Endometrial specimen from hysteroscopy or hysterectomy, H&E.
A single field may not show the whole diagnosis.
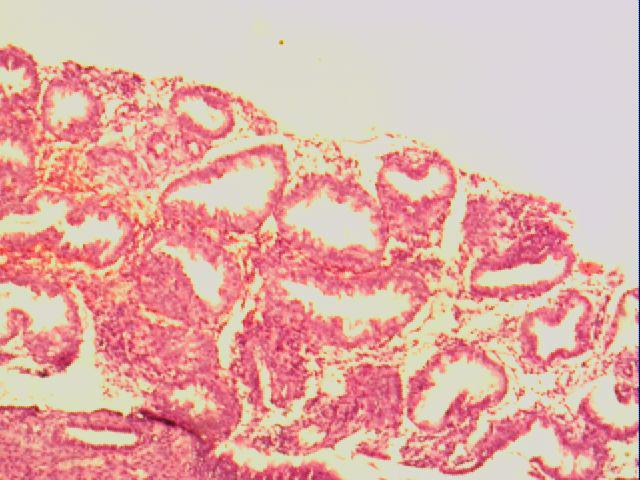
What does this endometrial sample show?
Normal secretory endometrium.